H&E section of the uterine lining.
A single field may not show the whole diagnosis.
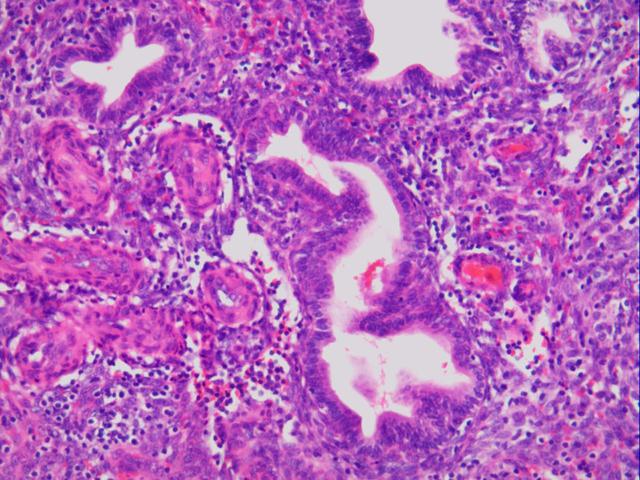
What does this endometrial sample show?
Benign endometrial polyp.